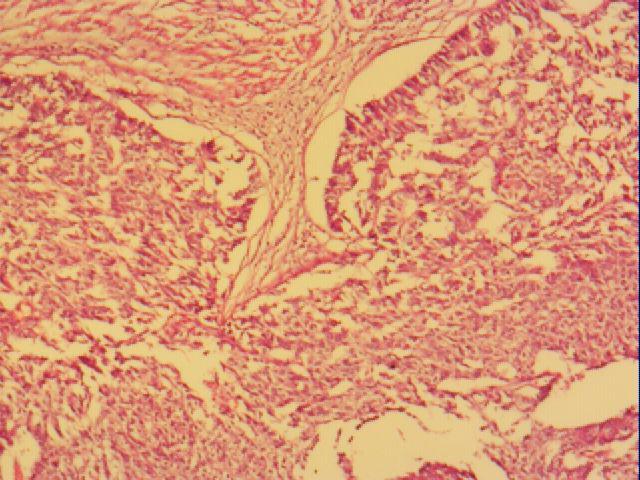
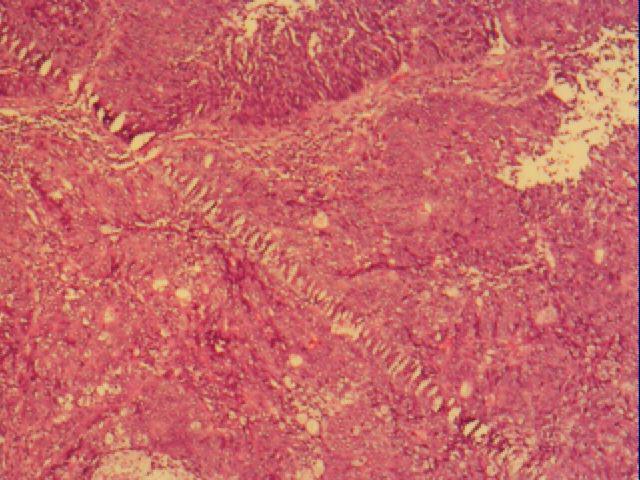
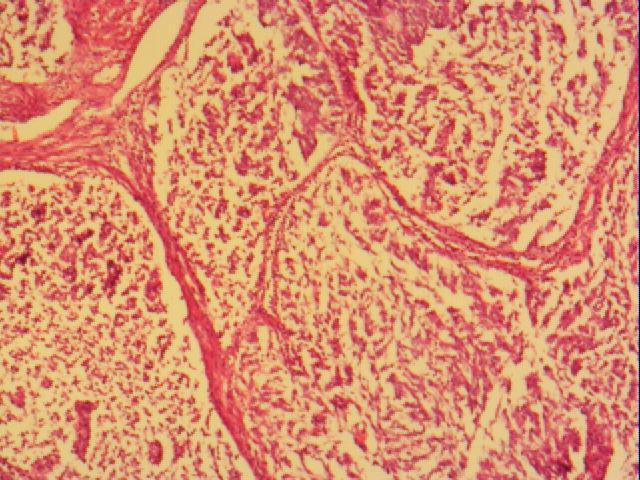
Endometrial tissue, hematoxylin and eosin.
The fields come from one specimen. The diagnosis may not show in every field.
Diagnosis: endometrial adenocarcinoma.